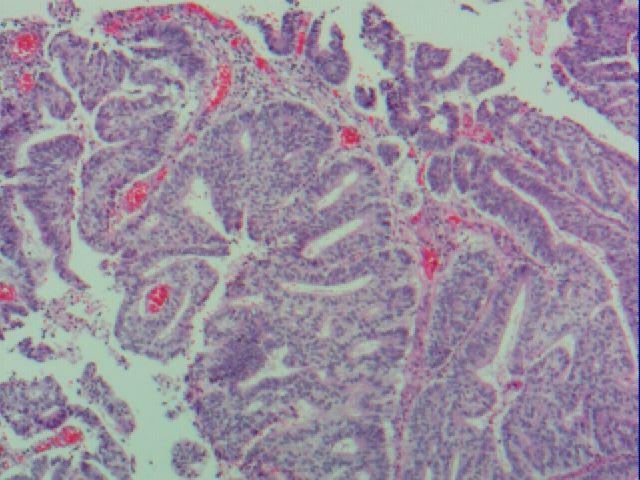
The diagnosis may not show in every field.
Endometrial tissue, hematoxylin and eosin.
Impression: adenocarcinoma of the endometrium.